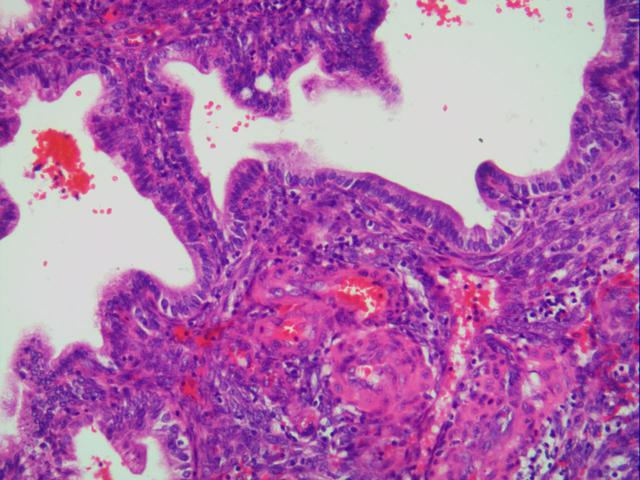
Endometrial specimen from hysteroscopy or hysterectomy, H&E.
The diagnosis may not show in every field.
Diagnosis: endometrial polyp.